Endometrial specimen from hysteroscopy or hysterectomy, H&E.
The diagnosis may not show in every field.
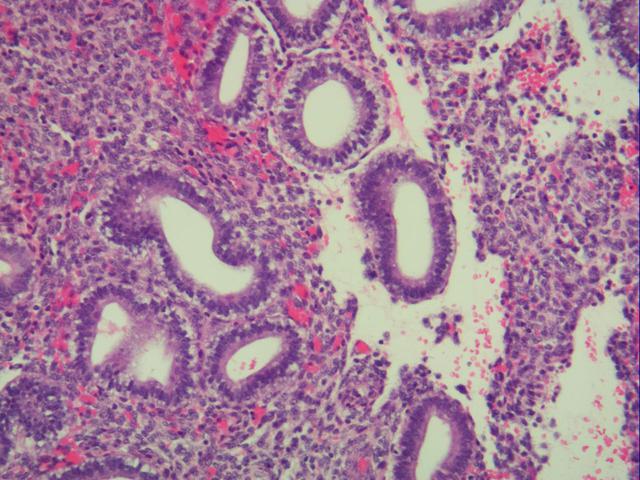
Diagnosis: normal endometrium, secretory (luteal) phase.